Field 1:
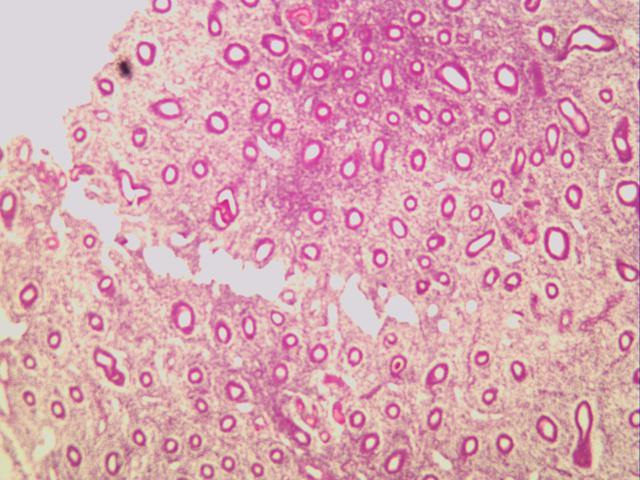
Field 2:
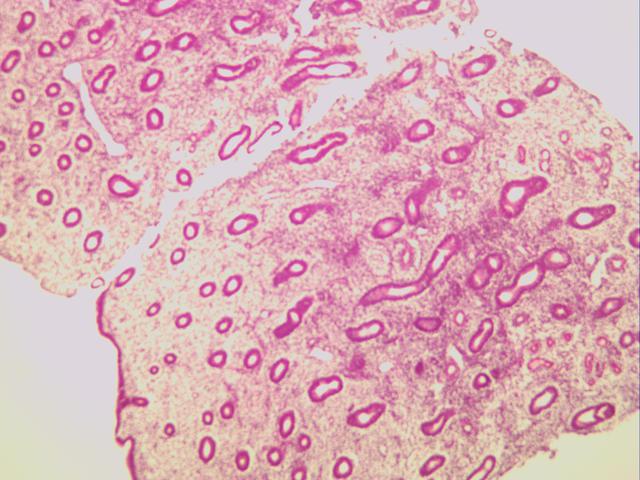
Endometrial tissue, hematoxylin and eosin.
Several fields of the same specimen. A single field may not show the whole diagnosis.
Impression: proliferative-phase endometrium.